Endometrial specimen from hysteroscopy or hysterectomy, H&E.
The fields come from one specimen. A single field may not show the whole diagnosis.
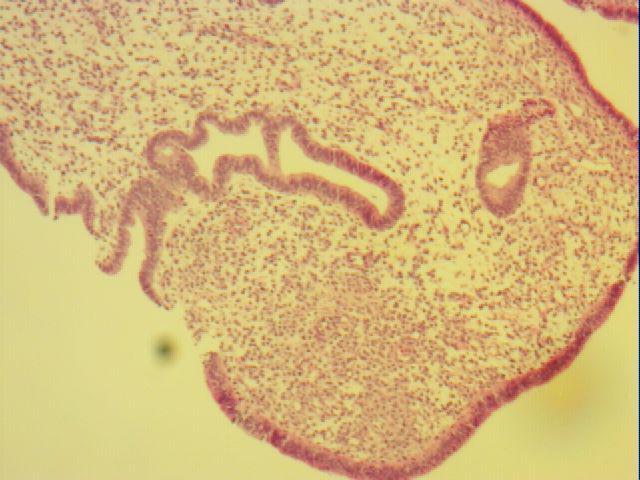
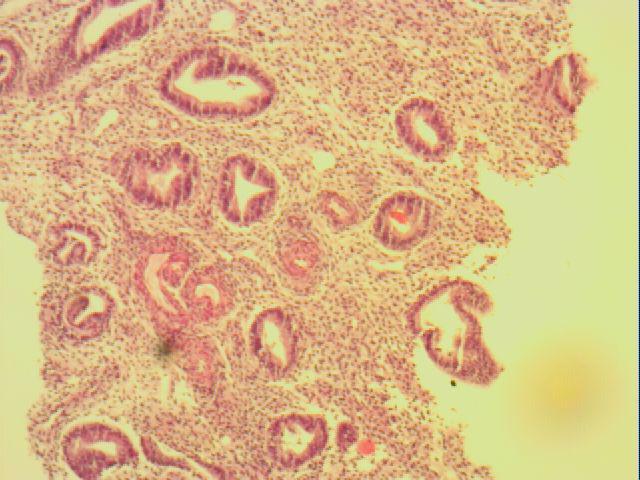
The findings are those of a benign endometrial polyp.